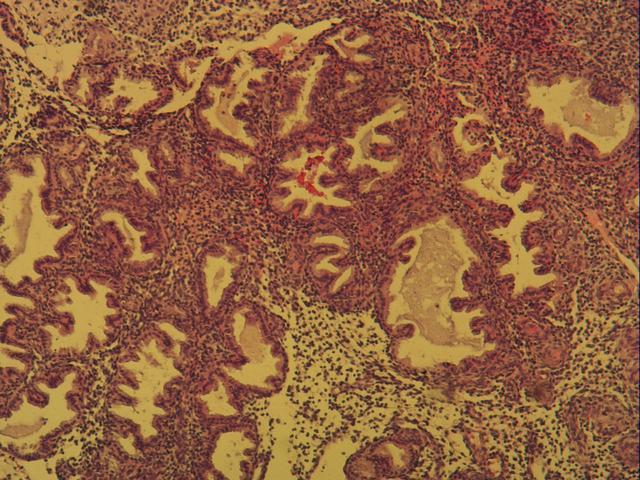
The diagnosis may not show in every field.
Endometrial specimen from hysteroscopy or hysterectomy, H&E.
The tissue shows secretory-phase endometrium.